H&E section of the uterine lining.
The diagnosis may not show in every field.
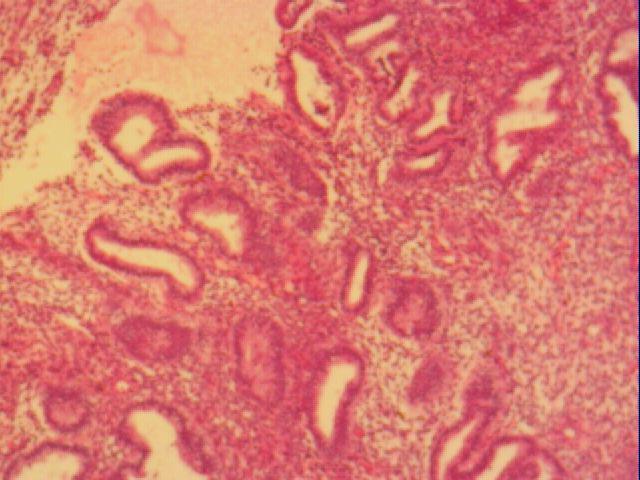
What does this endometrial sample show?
Normal endometrium, secretory (luteal) phase.